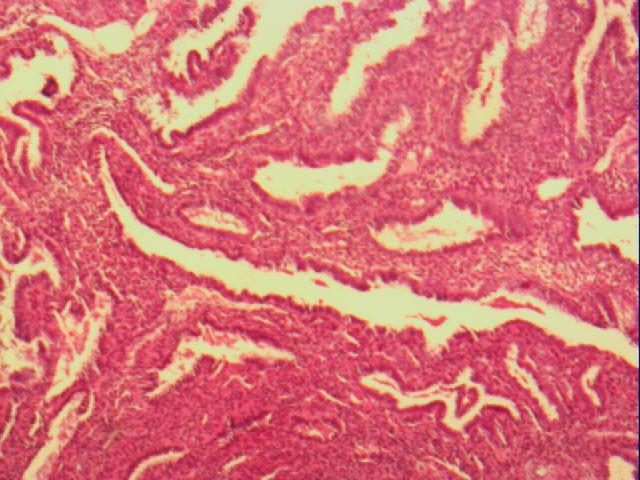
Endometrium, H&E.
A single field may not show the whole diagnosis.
The tissue shows normal secretory endometrium.